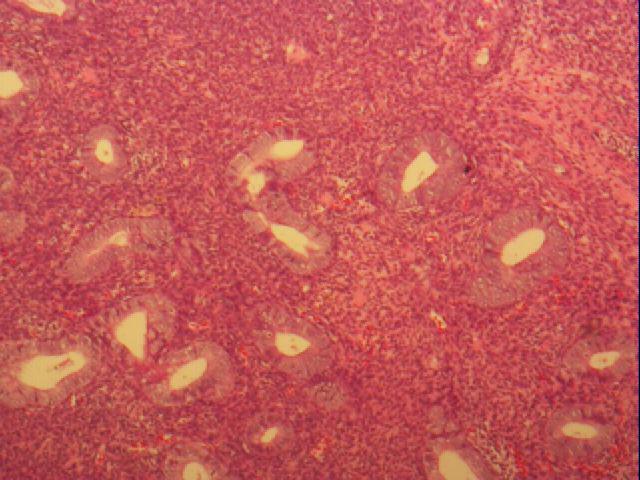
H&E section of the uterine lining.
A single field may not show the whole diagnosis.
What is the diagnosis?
Normal endometrium, proliferative (follicular) phase.